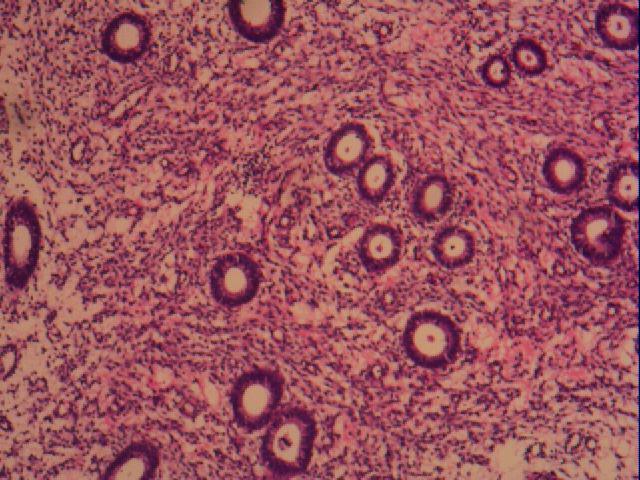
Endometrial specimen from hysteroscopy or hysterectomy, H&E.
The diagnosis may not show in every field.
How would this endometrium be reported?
Proliferative-phase endometrium.